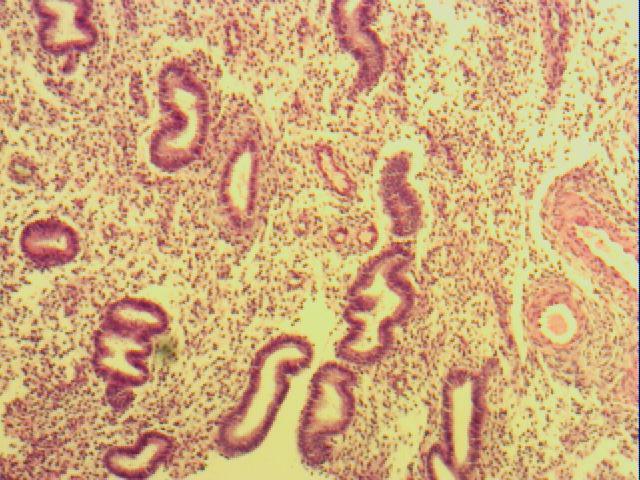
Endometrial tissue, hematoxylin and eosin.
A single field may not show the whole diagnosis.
Impression: benign endometrial polyp.